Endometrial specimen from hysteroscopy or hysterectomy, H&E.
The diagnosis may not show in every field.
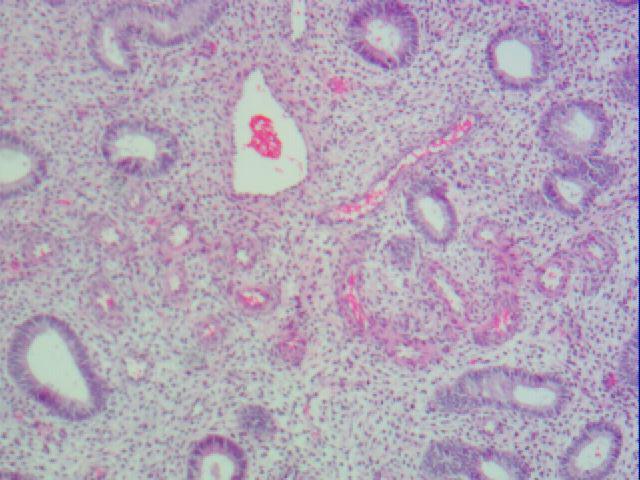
Impression: benign endometrial polyp.